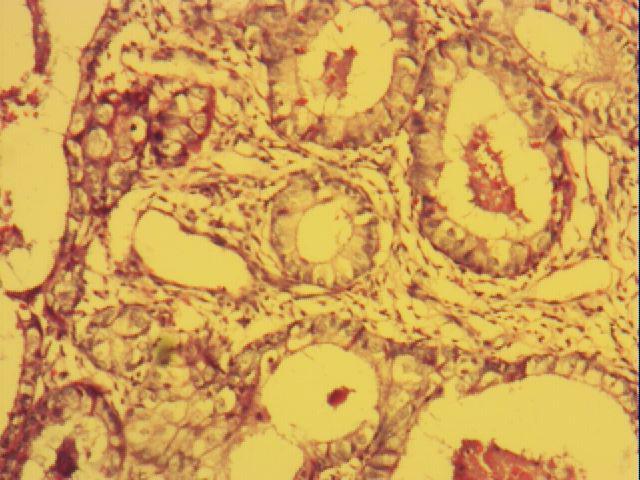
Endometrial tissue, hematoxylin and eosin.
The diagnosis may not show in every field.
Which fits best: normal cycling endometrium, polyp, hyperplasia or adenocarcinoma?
Hyperplasia.
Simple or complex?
Complex.